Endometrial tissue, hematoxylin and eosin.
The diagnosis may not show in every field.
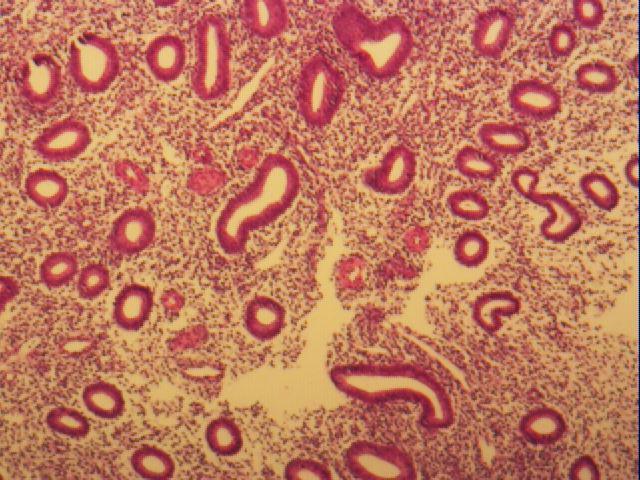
The findings are those of normal endometrium, proliferative (follicular) phase.